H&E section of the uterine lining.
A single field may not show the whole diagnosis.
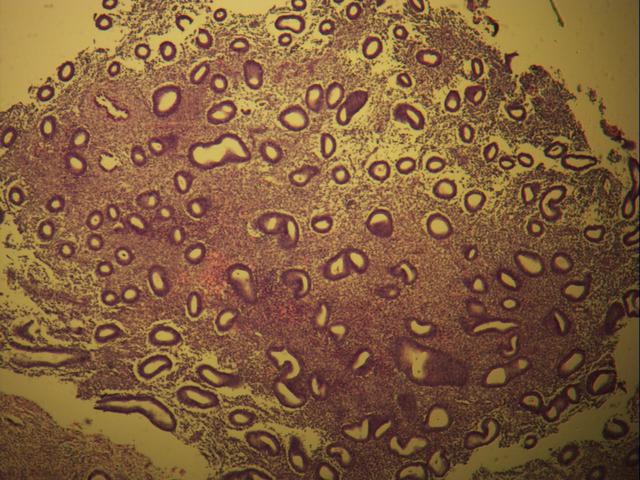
The findings are those of normal endometrium, proliferative (follicular) phase.